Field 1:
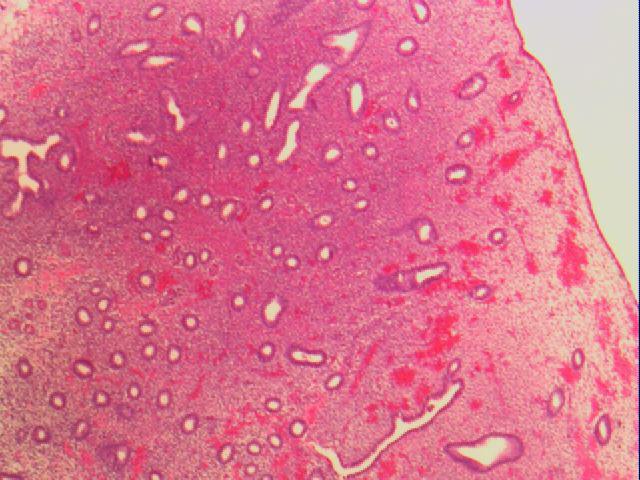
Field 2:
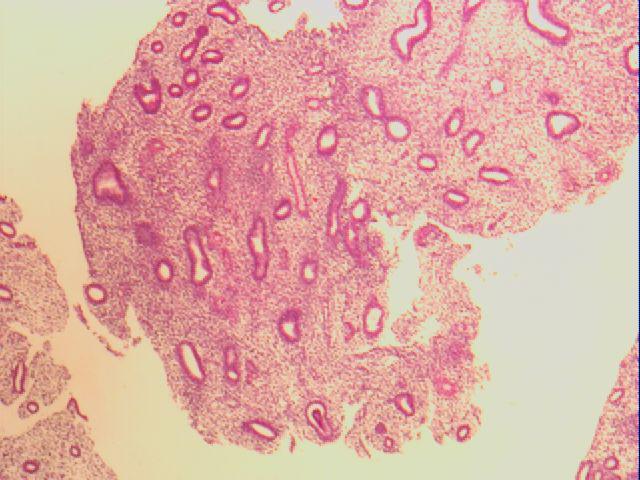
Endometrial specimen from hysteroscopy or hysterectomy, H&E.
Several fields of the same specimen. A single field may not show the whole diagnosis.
Diagnosis: endometrial polyp.